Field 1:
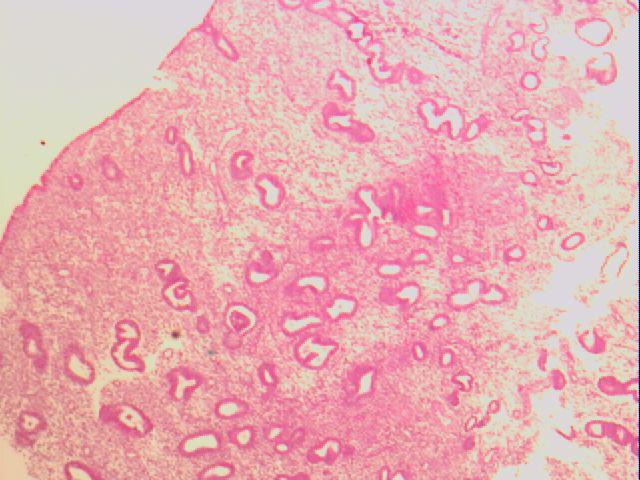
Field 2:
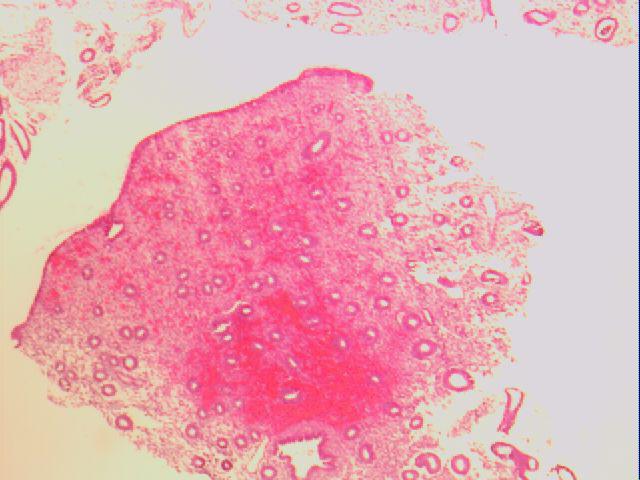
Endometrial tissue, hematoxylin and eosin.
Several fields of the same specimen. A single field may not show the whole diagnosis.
Impression: proliferative-phase endometrium.